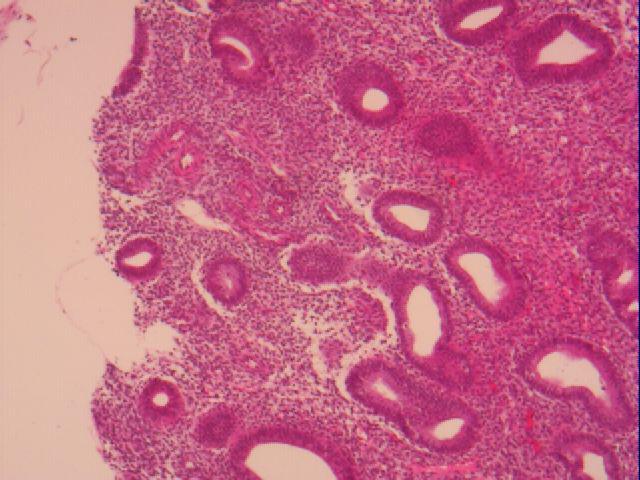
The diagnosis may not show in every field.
Endometrium, H&E.
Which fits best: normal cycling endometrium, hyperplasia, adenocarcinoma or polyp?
Polyp.